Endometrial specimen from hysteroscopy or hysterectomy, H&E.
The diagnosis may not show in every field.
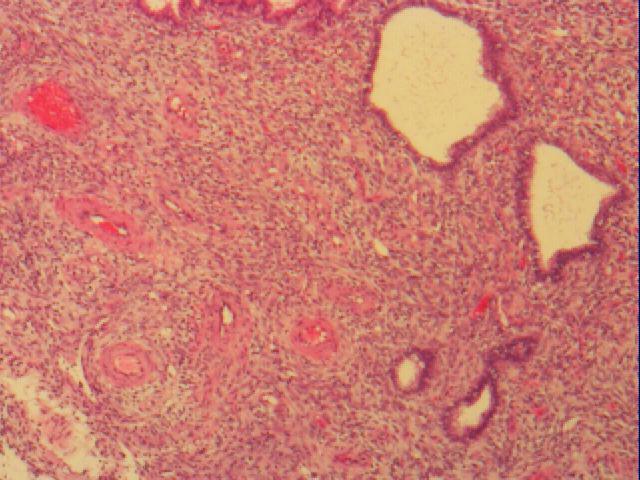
Diagnosis: endometrial polyp.